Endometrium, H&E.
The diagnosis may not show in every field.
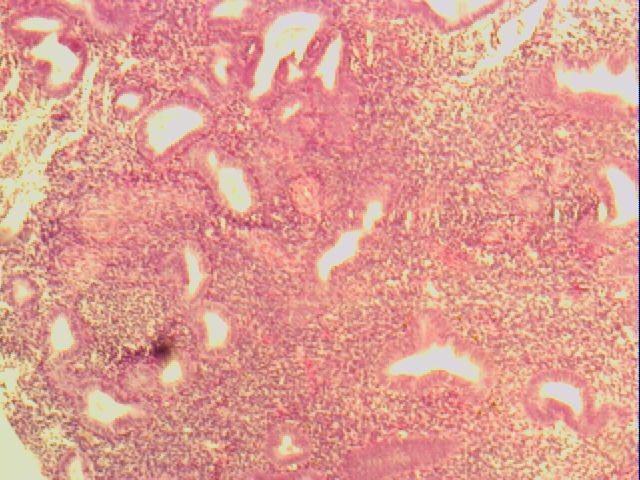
The findings are those of a benign endometrial polyp.